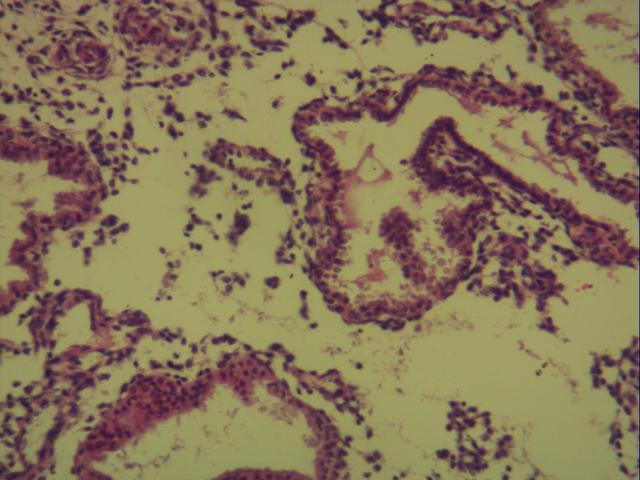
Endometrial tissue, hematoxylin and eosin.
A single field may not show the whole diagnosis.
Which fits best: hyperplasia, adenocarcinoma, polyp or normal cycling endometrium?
Normal cycling endometrium.
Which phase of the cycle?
Secretory.